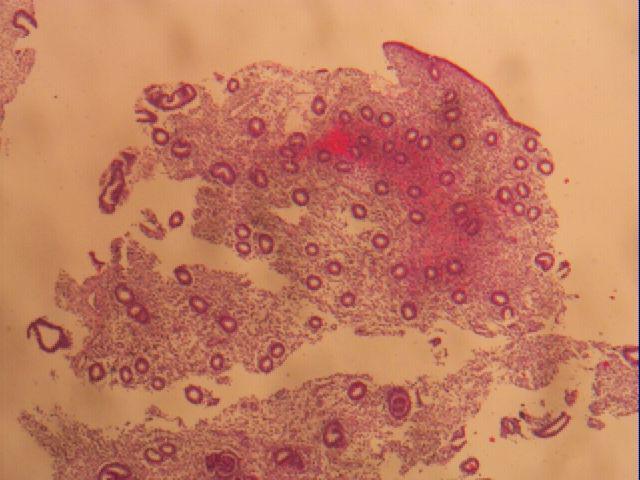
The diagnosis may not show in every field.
Endometrium, H&E.
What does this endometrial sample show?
Proliferative-phase endometrium.